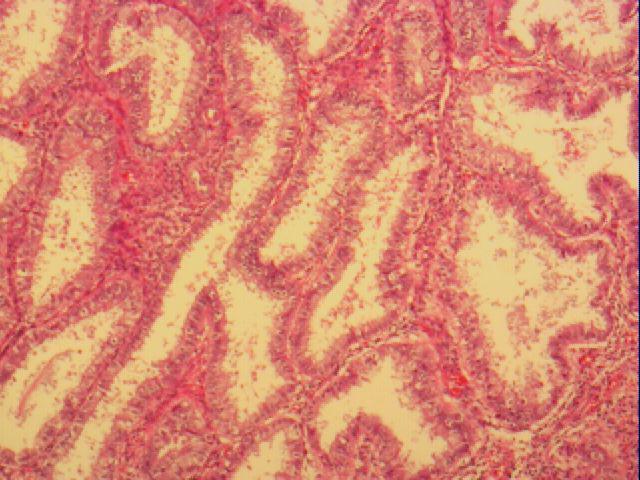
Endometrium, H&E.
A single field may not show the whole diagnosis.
The tissue shows secretory-phase endometrium.